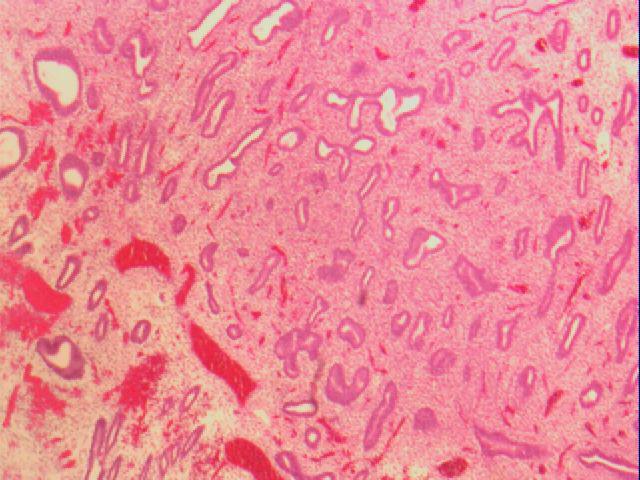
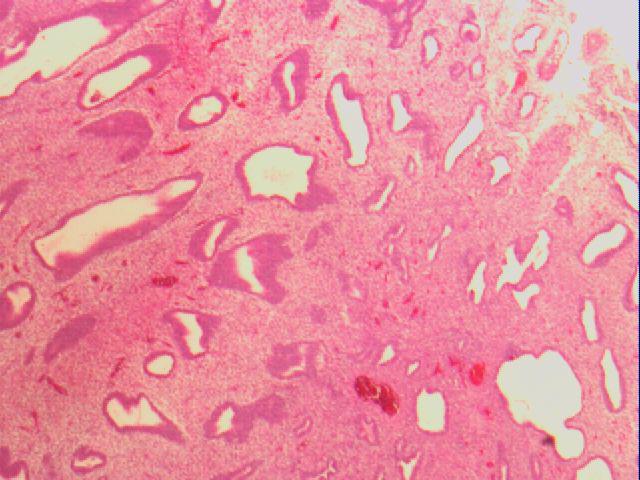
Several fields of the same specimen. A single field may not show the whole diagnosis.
Endometrium, H&E.
The tissue shows a benign endometrial polyp.